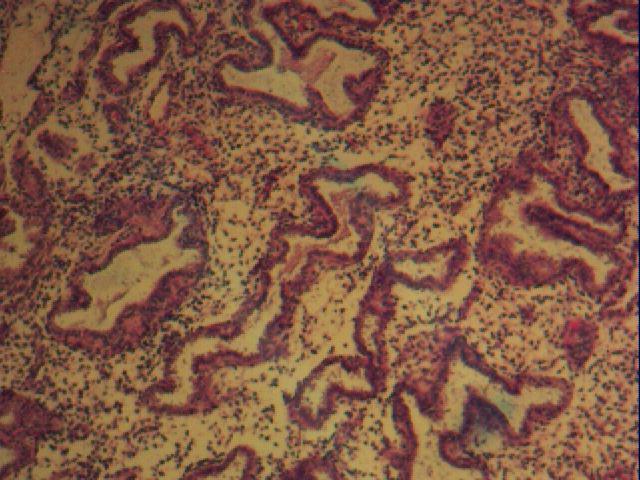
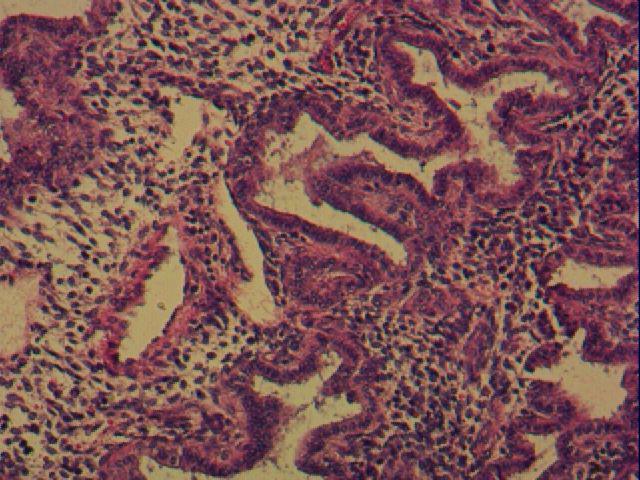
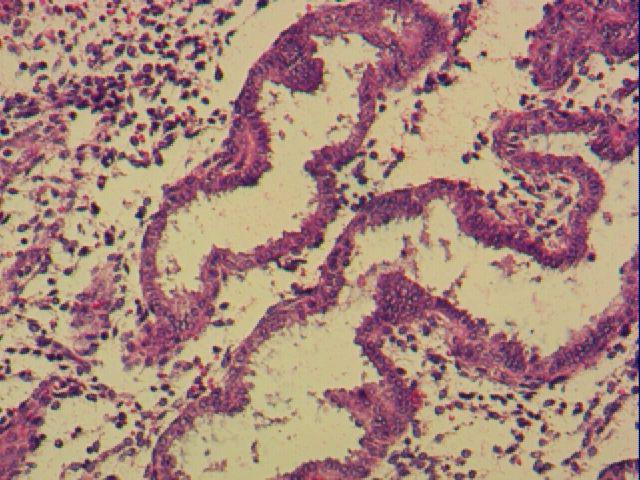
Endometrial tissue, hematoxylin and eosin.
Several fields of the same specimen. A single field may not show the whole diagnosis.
Diagnosis: secretory-phase endometrium.